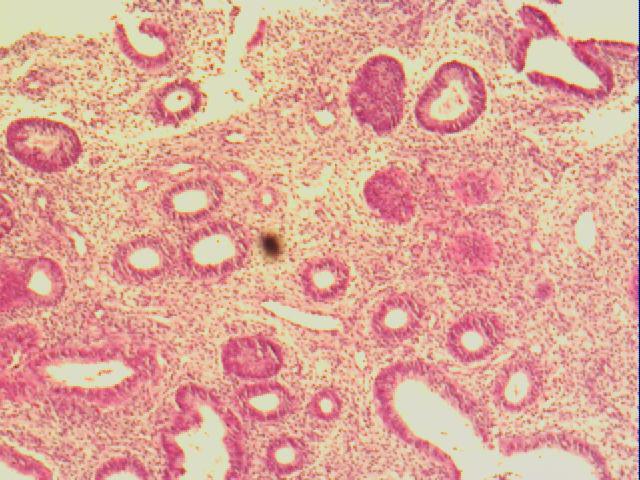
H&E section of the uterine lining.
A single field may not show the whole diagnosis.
Appearances are of normal proliferative endometrium.